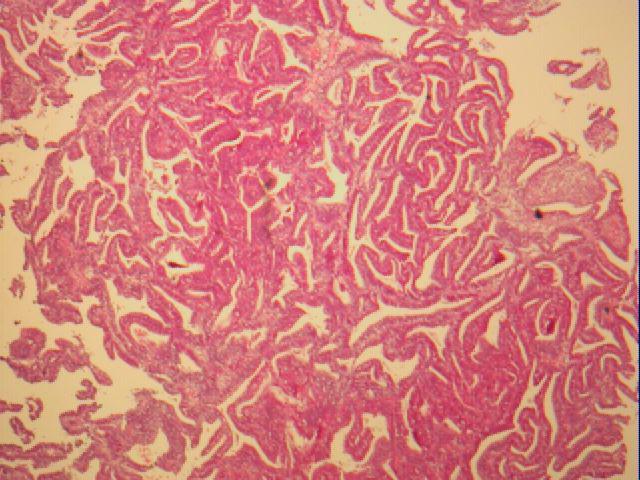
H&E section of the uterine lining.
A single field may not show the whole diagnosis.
The findings are those of adenocarcinoma of the endometrium.